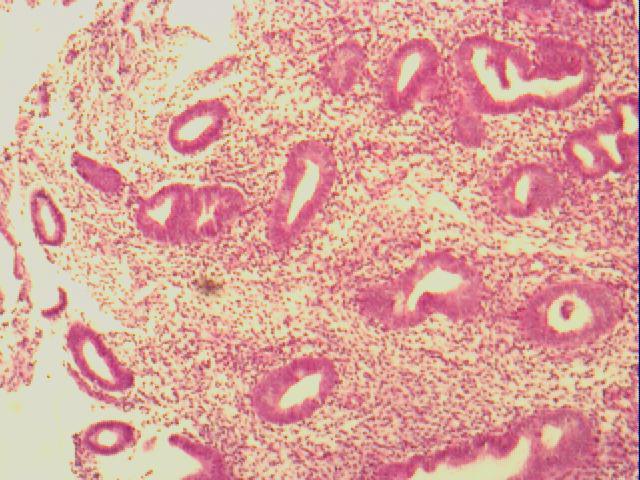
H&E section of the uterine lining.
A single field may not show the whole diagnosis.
Diagnosis: normal endometrium, proliferative (follicular) phase.